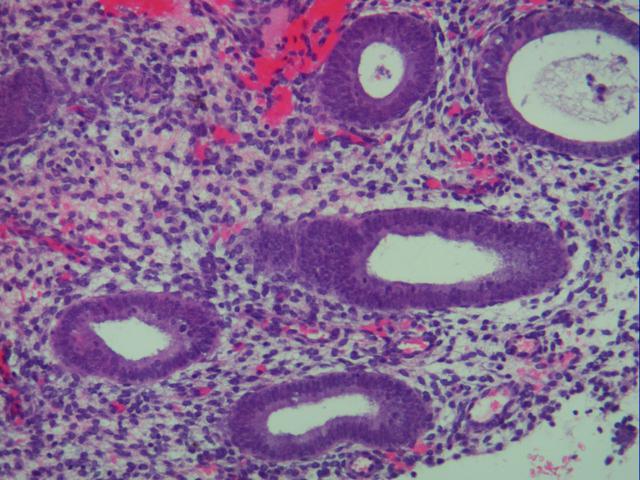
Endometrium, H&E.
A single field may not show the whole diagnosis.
Appearances are of proliferative-phase endometrium.